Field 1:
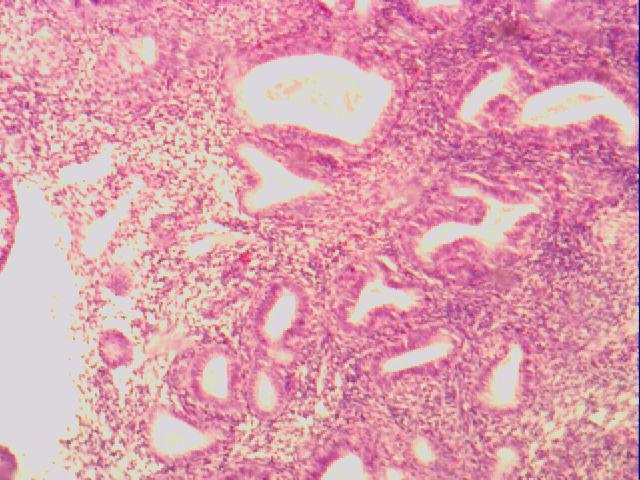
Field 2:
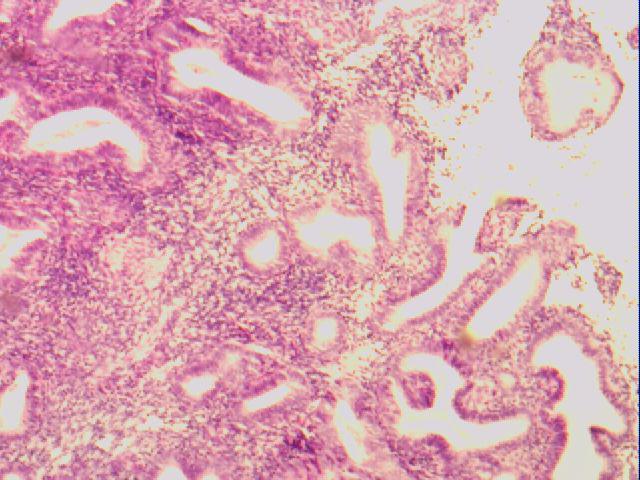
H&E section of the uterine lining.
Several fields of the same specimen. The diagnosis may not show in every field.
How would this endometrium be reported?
Complex endometrial hyperplasia.